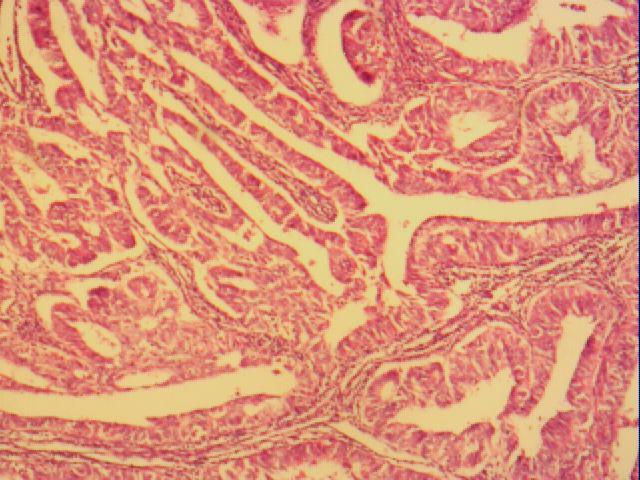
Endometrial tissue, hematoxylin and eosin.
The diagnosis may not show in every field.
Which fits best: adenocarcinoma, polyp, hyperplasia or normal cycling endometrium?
Adenocarcinoma.